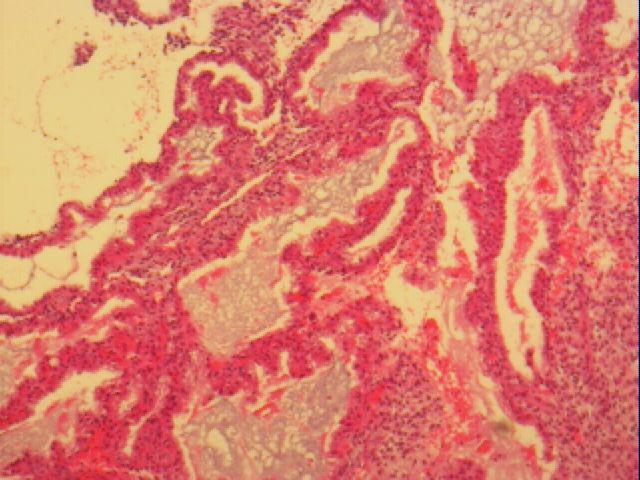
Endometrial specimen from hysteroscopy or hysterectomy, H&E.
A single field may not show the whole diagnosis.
The tissue shows normal endometrium, secretory (luteal) phase.